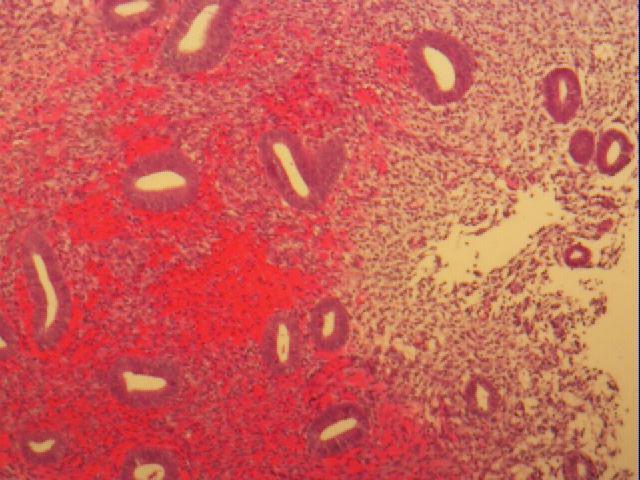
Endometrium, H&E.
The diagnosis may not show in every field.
The findings are those of normal proliferative endometrium.